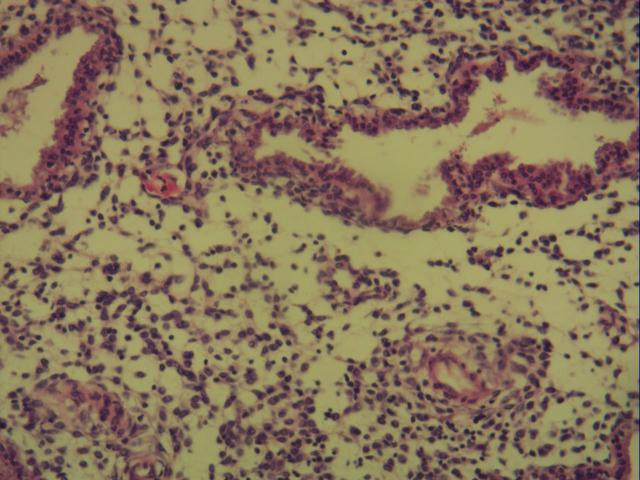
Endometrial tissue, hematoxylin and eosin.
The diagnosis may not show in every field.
The tissue shows normal secretory endometrium.